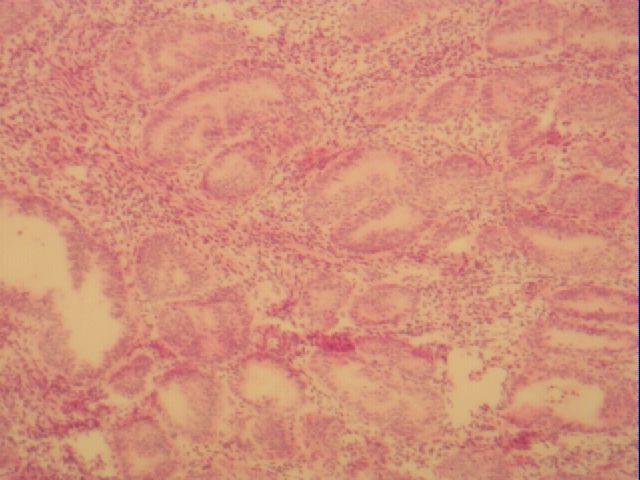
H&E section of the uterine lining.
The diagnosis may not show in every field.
Appearances are of complex endometrial hyperplasia.